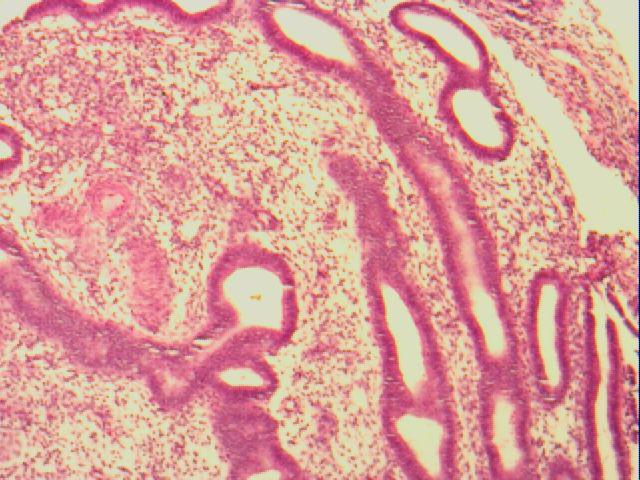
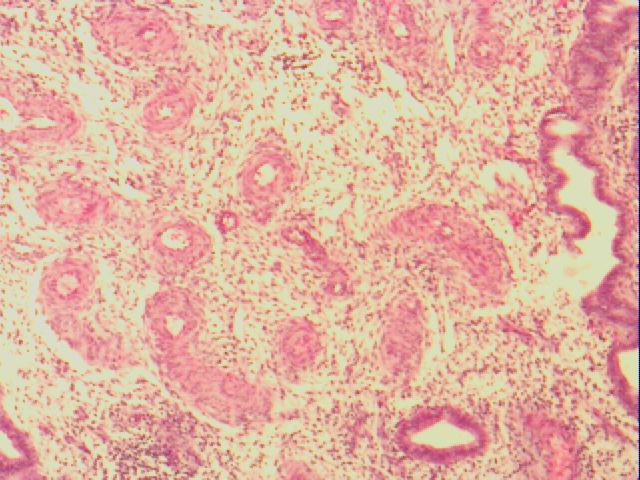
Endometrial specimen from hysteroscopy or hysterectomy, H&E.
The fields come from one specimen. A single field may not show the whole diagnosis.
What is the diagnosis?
Endometrial polyp.